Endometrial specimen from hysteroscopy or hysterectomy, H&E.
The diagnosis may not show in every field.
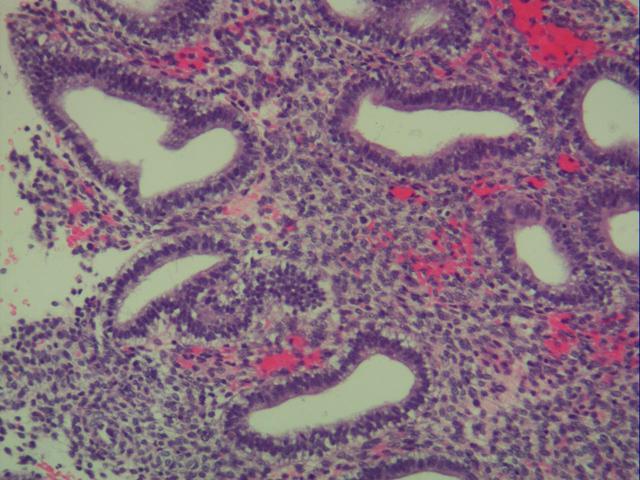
Diagnosis: normal secretory endometrium.